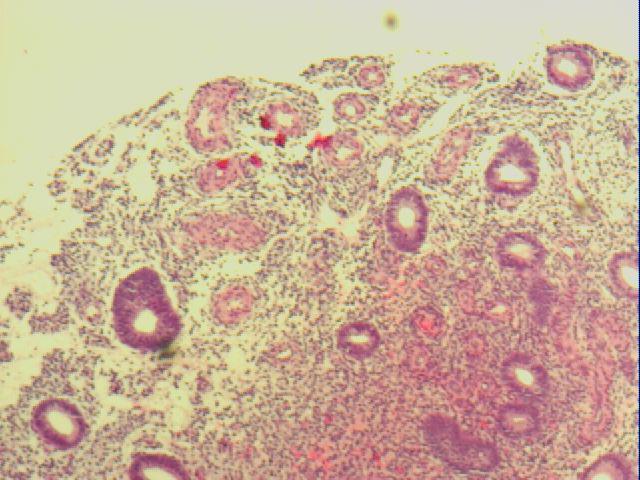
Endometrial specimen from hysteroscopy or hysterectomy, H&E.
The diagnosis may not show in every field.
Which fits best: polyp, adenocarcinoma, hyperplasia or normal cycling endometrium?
Normal cycling endometrium.
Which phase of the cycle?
Proliferative.